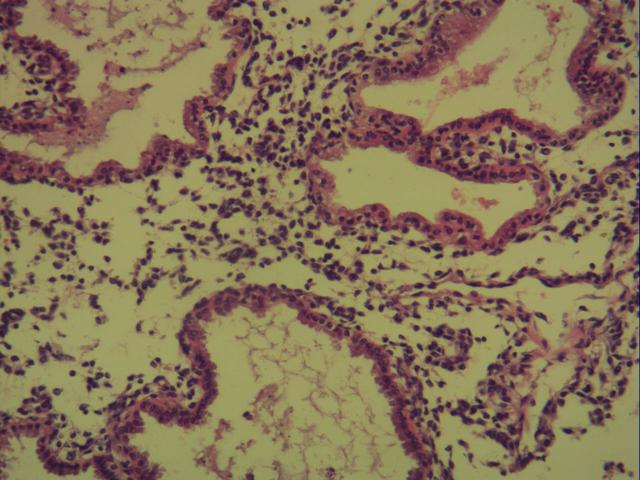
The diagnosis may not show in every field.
Endometrial specimen from hysteroscopy or hysterectomy, H&E.
The tissue shows secretory-phase endometrium.